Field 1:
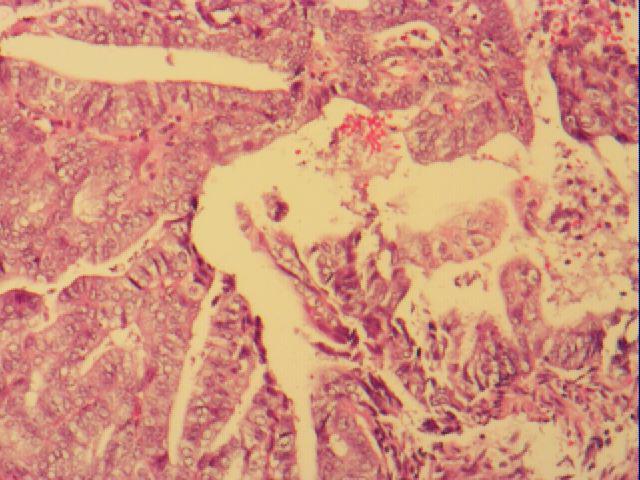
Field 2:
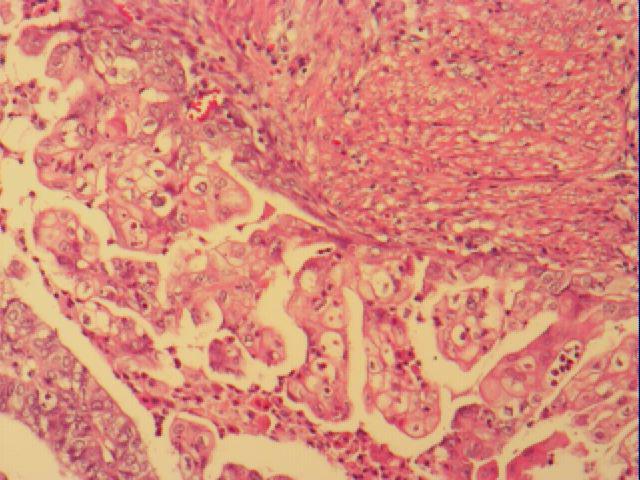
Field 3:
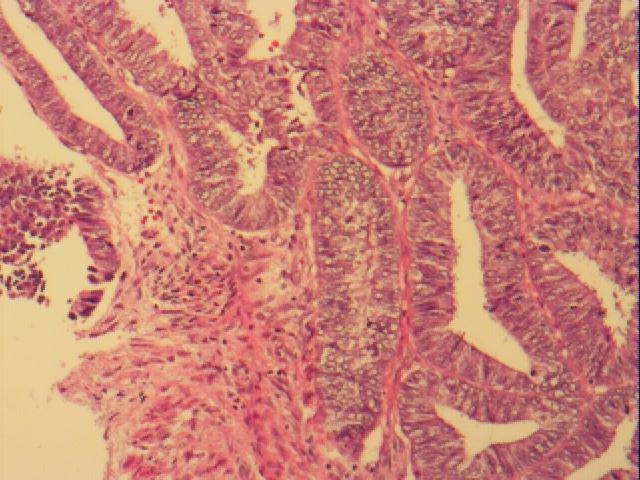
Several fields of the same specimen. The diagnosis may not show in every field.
H&E section of the uterine lining.
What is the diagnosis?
Endometrial adenocarcinoma.